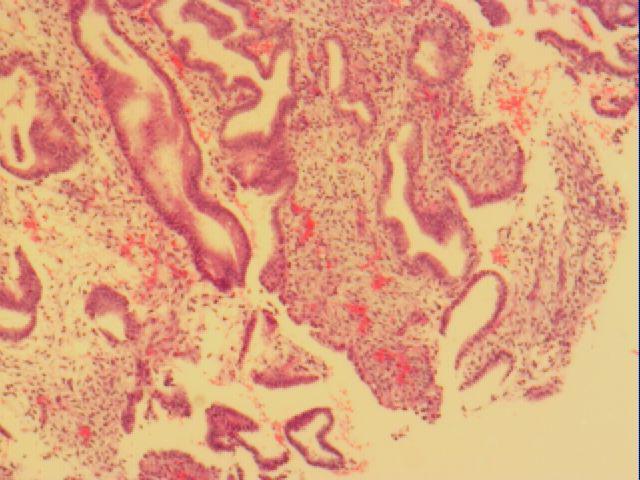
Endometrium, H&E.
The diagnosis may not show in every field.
Diagnosis: normal endometrium, secretory (luteal) phase.